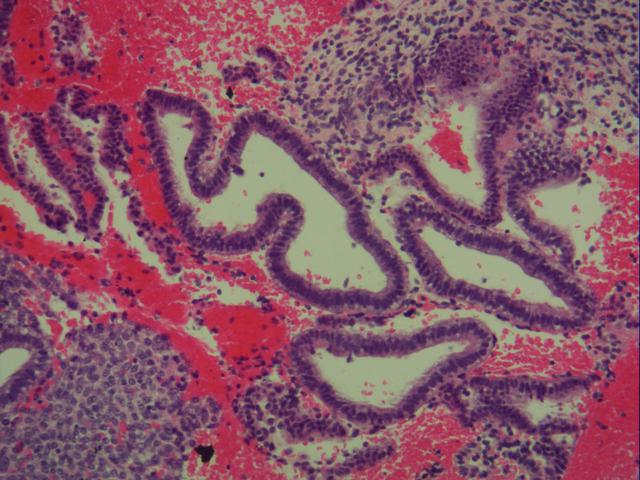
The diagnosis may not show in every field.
Endometrial specimen from hysteroscopy or hysterectomy, H&E.
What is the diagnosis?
Normal secretory endometrium.